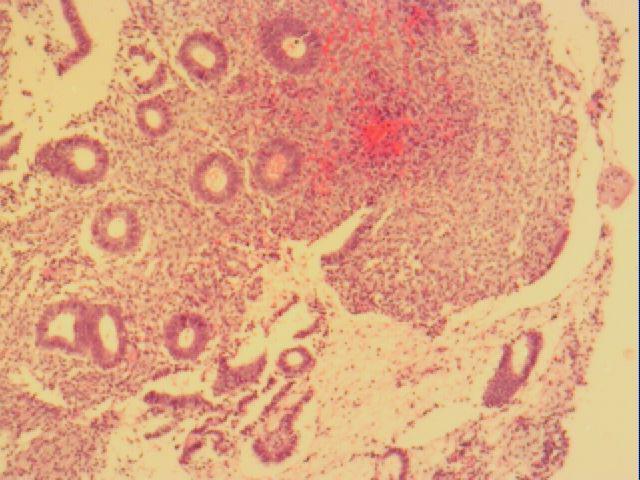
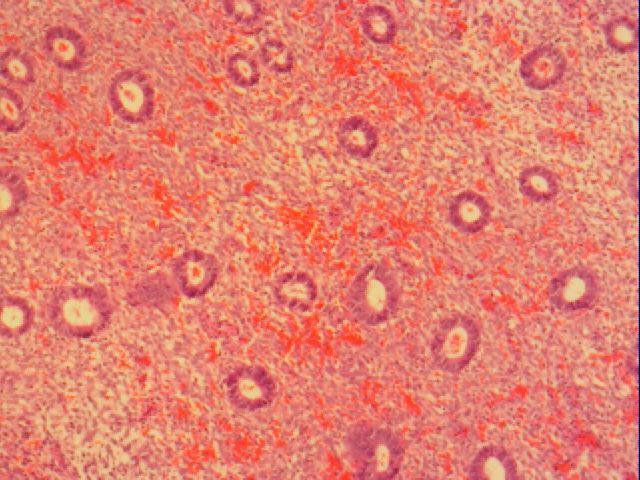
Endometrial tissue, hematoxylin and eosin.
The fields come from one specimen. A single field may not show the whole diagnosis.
Diagnosis: normal endometrium, proliferative (follicular) phase.